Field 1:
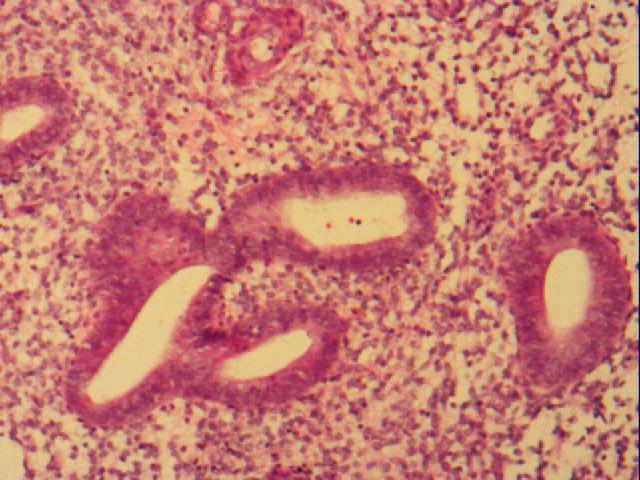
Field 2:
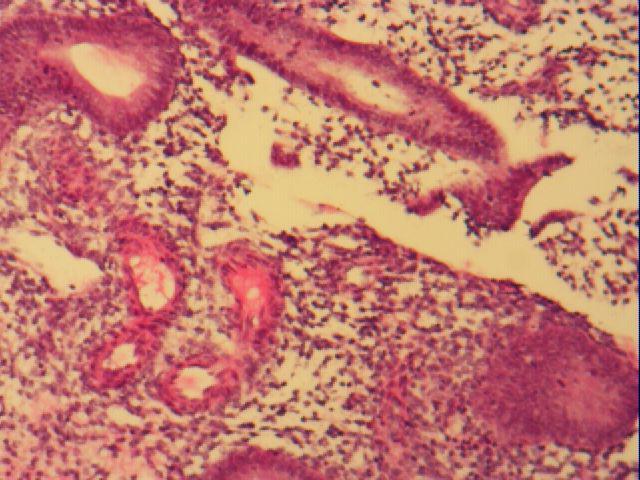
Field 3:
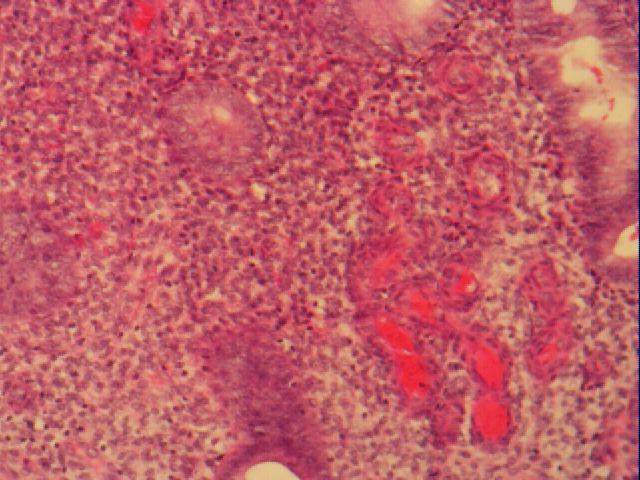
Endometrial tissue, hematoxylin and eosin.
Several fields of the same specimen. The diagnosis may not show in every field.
The findings are those of a benign endometrial polyp.